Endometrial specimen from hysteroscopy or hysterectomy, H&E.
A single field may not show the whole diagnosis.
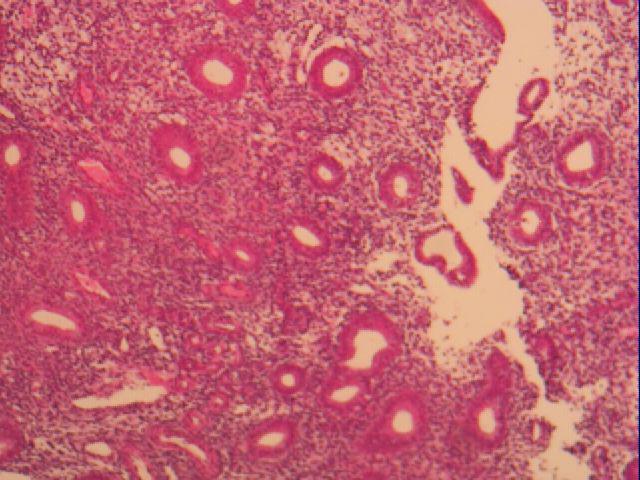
Diagnosis: proliferative-phase endometrium.